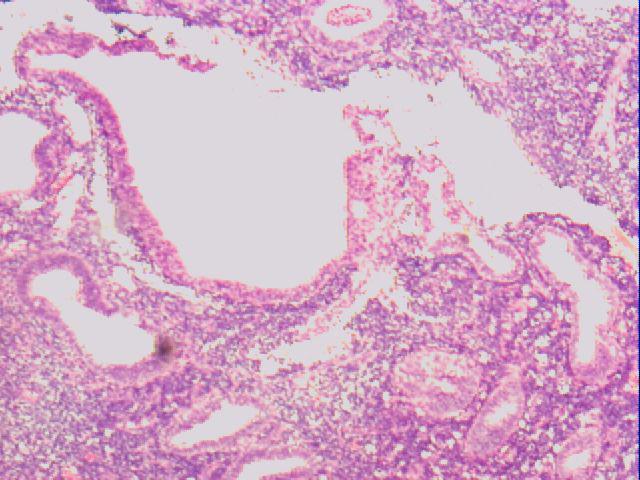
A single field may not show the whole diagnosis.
H&E section of the uterine lining.
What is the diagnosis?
Endometrial hyperplasia, complex pattern.